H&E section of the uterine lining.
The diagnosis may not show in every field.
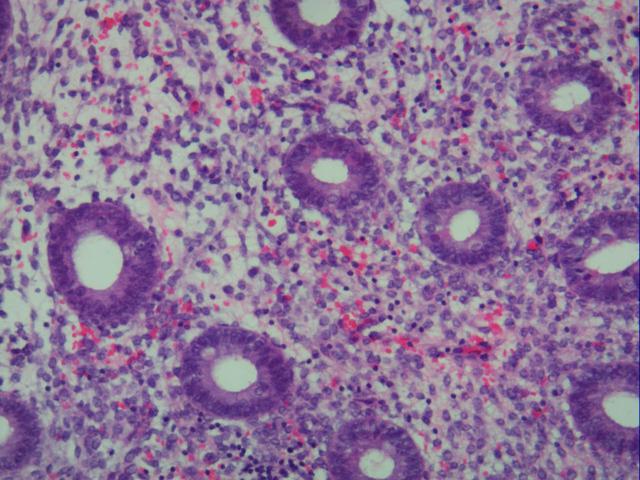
The tissue shows normal proliferative endometrium.